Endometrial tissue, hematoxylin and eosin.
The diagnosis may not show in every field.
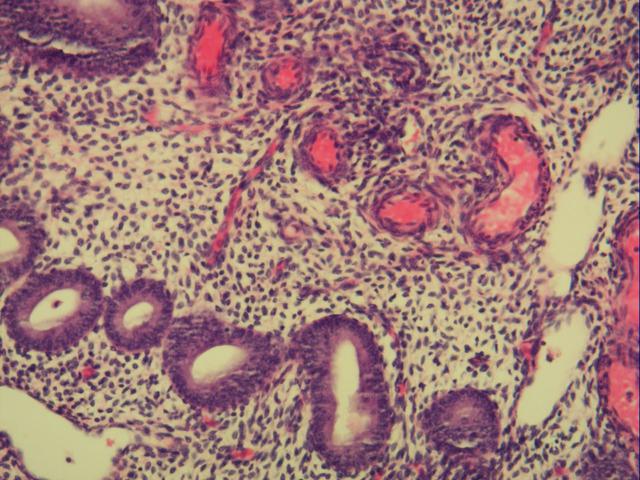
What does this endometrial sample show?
Benign endometrial polyp.